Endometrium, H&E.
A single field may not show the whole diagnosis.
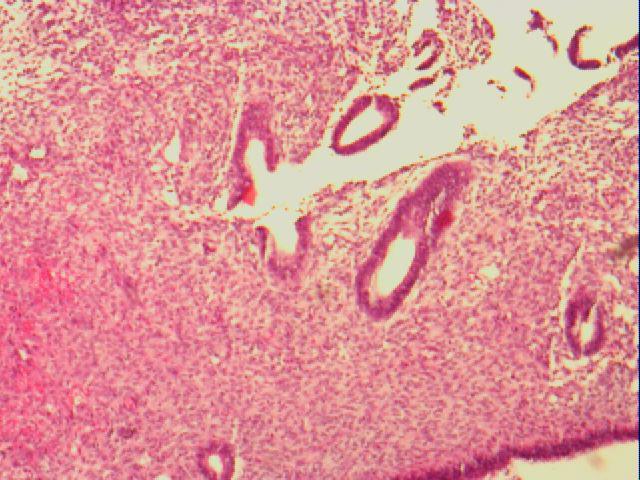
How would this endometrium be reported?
Normal endometrium, proliferative (follicular) phase.